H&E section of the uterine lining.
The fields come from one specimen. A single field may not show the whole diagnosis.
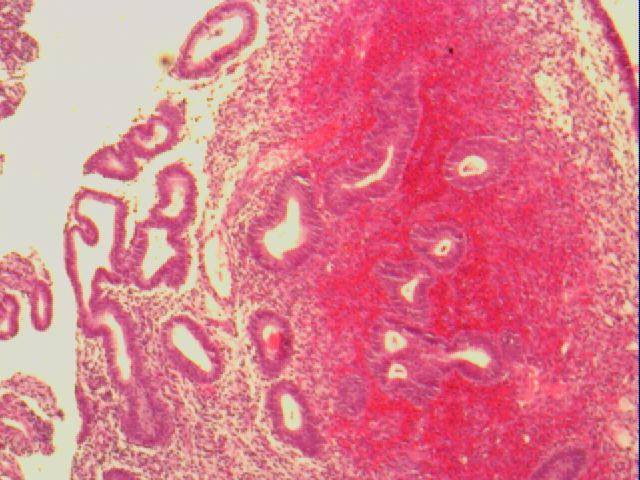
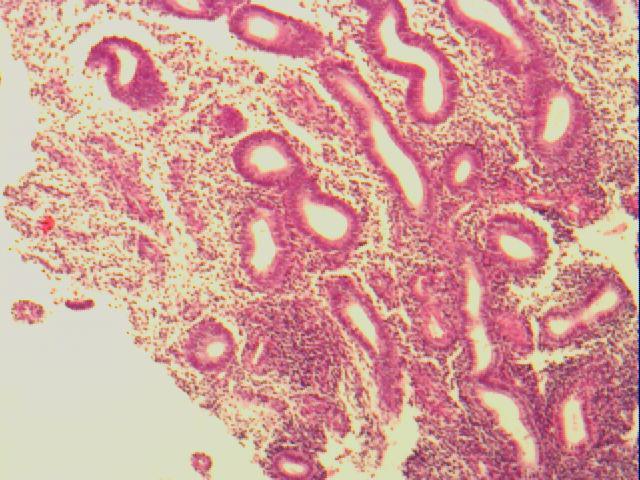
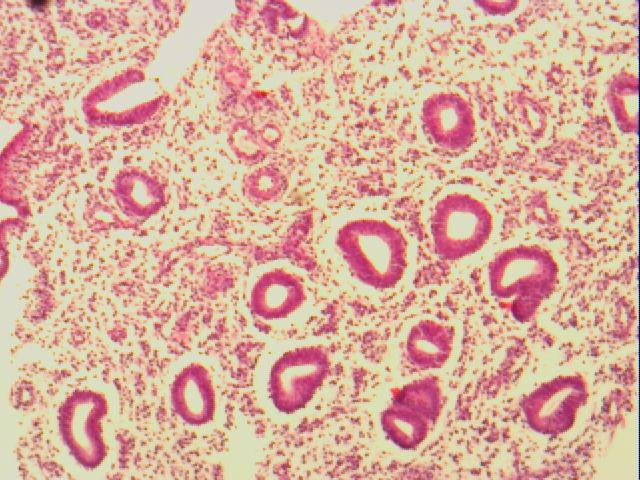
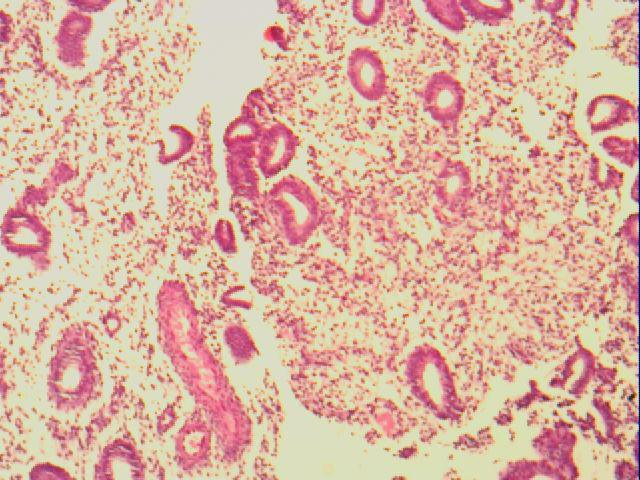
Impression: benign endometrial polyp.